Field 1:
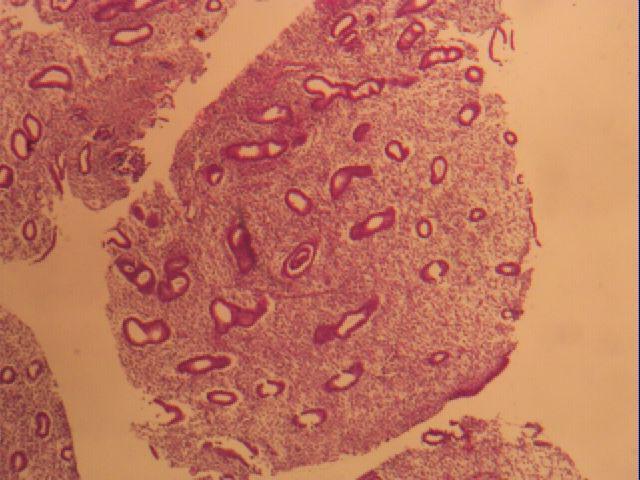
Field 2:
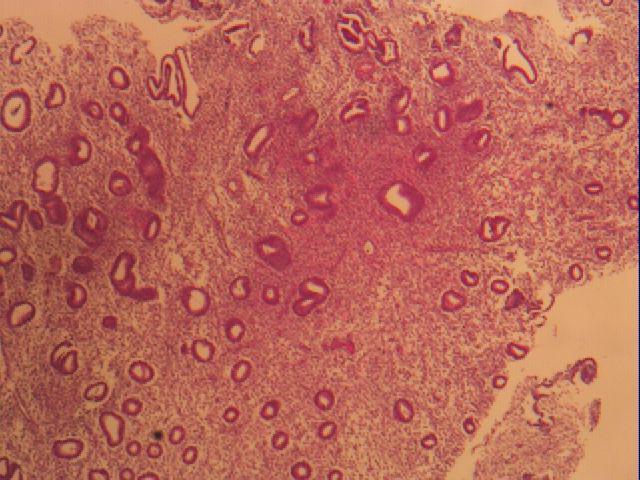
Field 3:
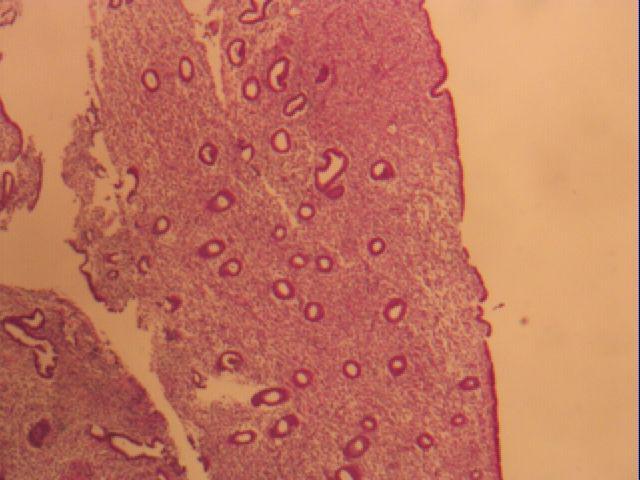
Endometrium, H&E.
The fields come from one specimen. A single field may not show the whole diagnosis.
Diagnosis: benign endometrial polyp.